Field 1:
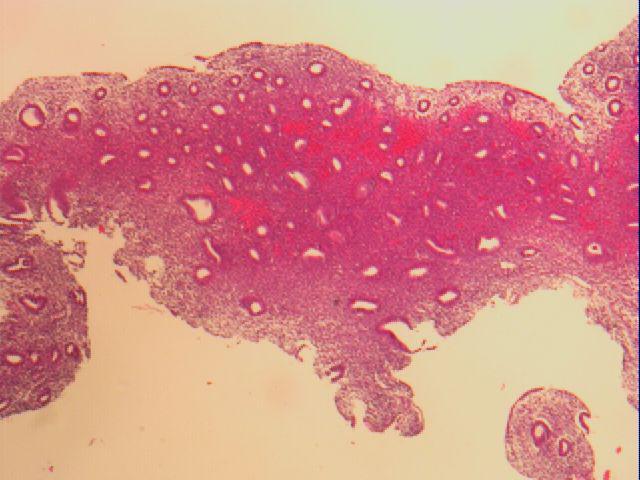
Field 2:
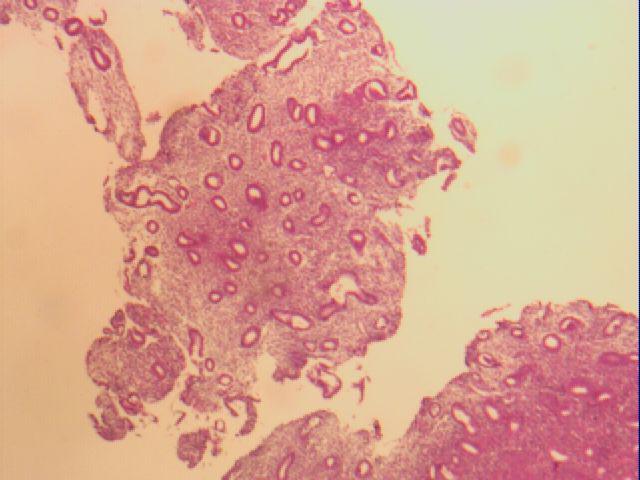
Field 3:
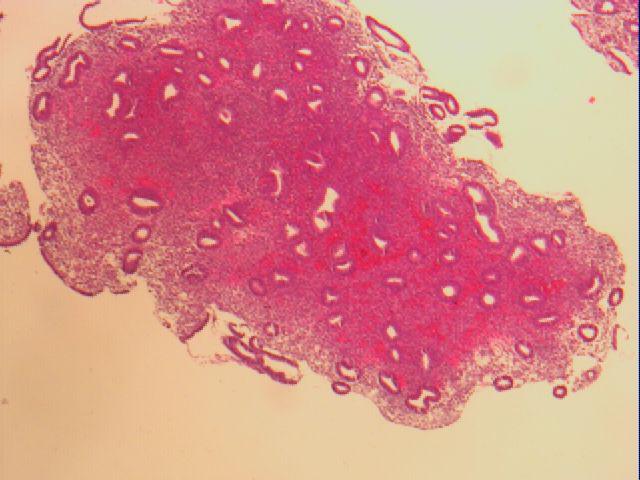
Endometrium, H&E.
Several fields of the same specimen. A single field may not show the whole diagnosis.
Appearances are of a benign endometrial polyp.